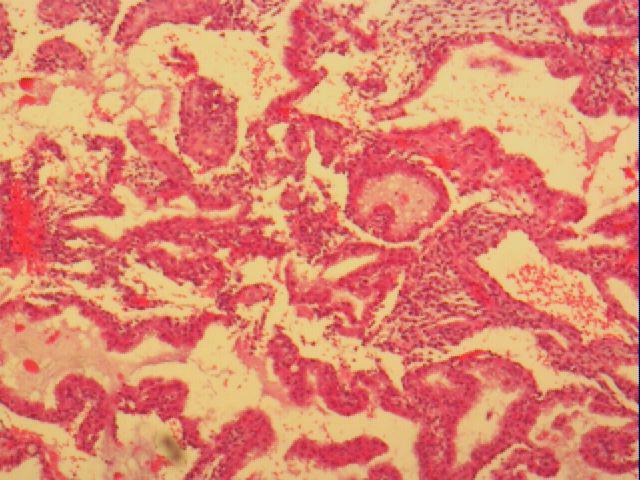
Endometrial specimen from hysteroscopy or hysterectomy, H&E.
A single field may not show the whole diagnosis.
The findings are those of normal secretory endometrium.